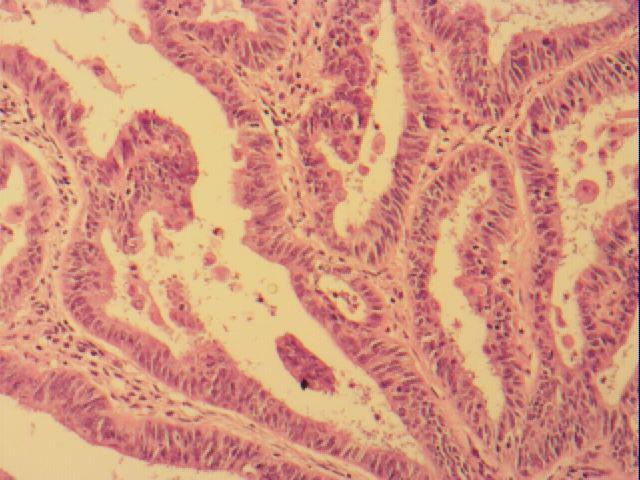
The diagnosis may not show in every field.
Endometrium, H&E.
Diagnosis: endometrial adenocarcinoma.